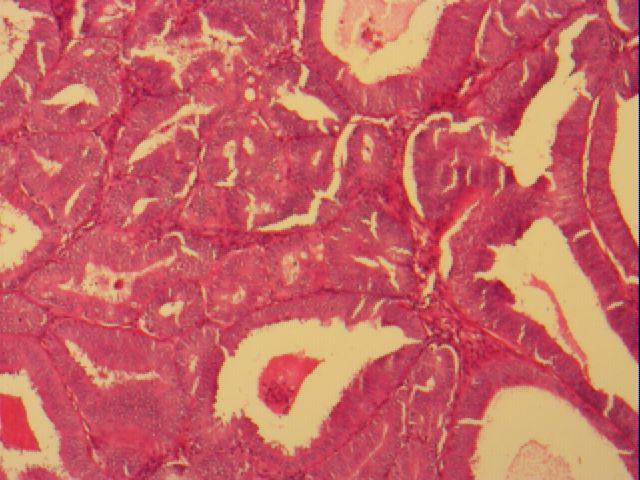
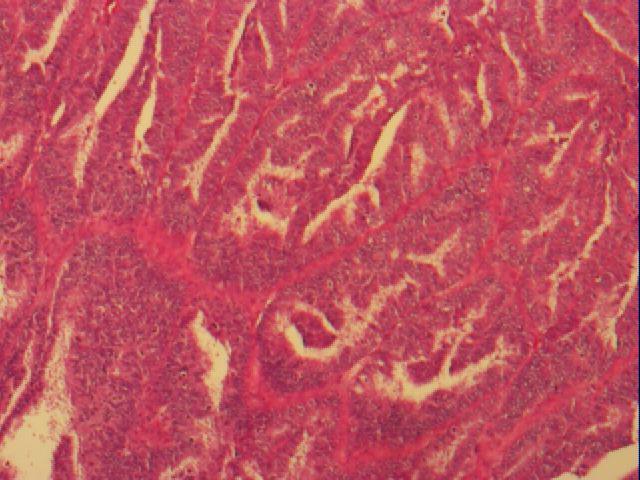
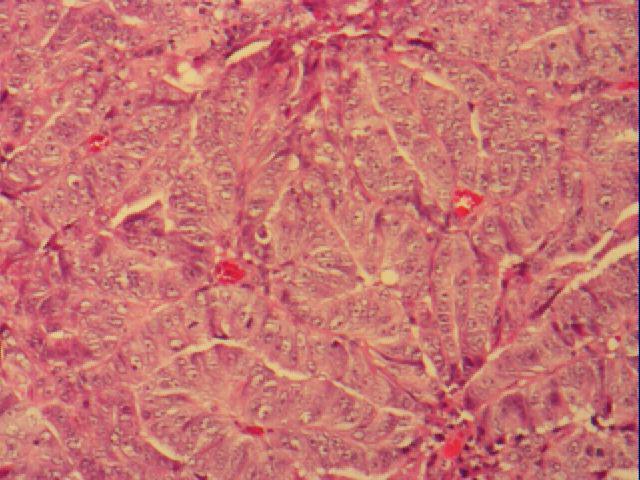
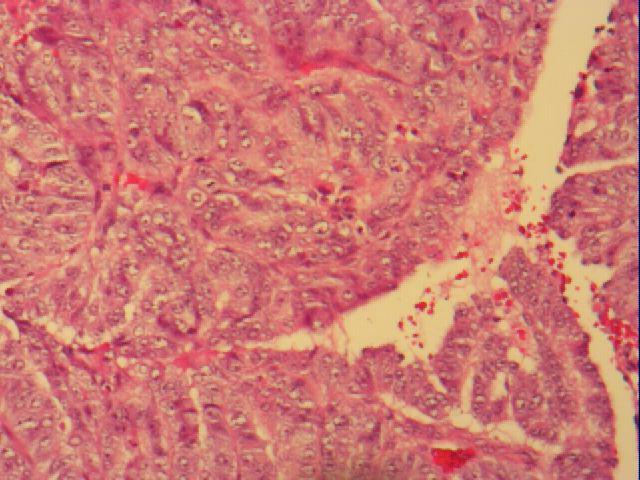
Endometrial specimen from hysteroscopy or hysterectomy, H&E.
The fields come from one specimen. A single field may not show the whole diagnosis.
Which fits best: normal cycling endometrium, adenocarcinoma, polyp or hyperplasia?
Adenocarcinoma.